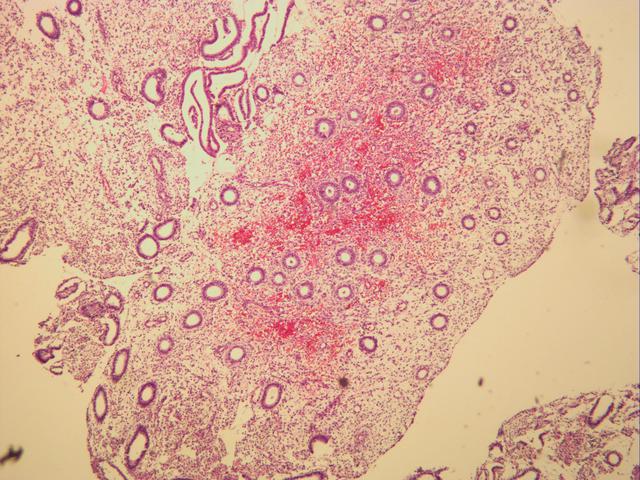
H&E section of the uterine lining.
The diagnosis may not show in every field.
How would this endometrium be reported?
Proliferative-phase endometrium.